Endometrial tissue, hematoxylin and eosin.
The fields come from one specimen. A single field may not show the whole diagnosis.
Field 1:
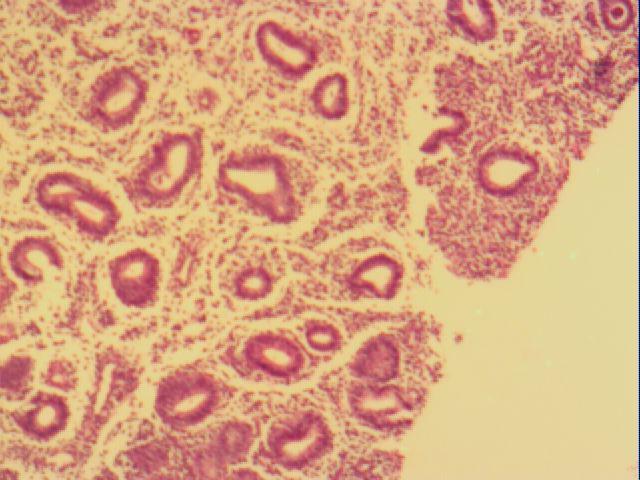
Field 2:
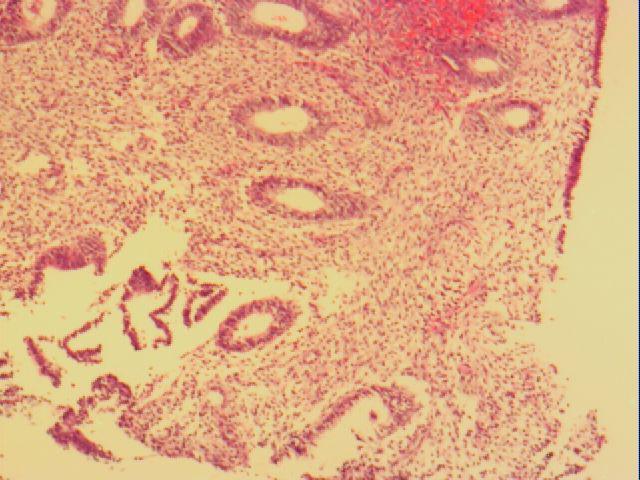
The tissue shows an endometrial polyp.